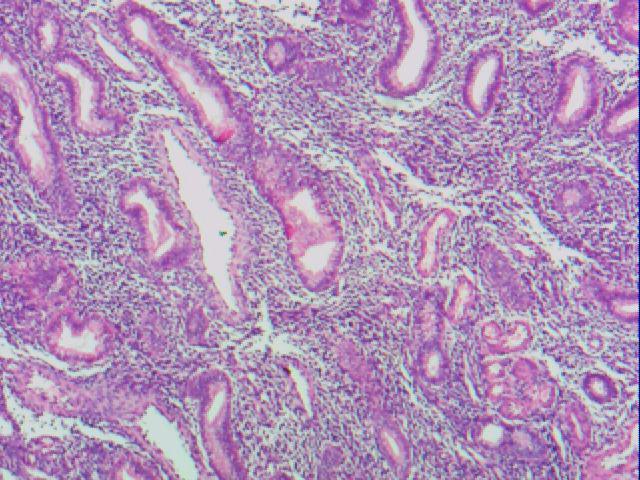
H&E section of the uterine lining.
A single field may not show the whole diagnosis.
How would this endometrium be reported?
Benign endometrial polyp.